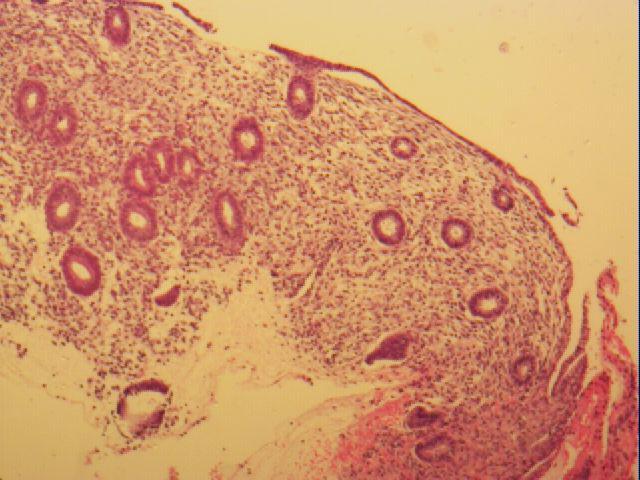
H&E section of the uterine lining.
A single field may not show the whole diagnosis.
The findings are those of proliferative-phase endometrium.